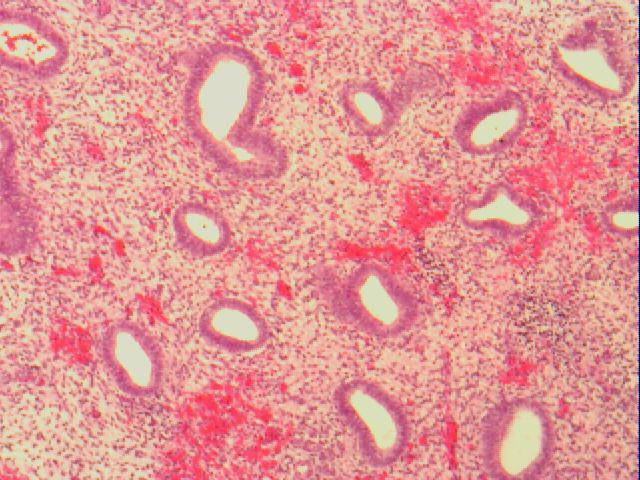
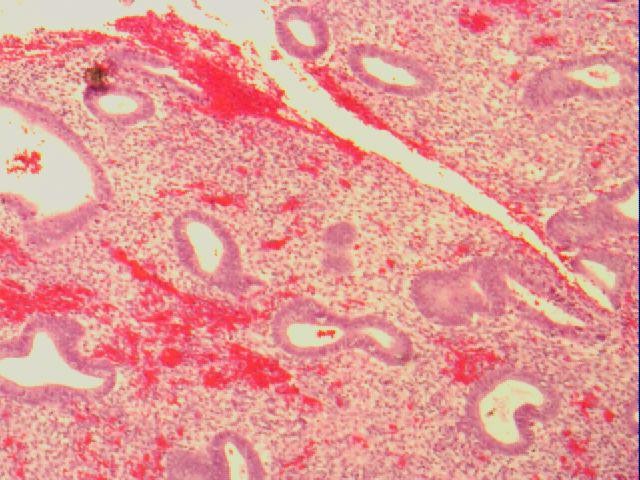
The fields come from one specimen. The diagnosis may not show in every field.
Endometrial specimen from hysteroscopy or hysterectomy, H&E.
Appearances are of normal endometrium, proliferative (follicular) phase.